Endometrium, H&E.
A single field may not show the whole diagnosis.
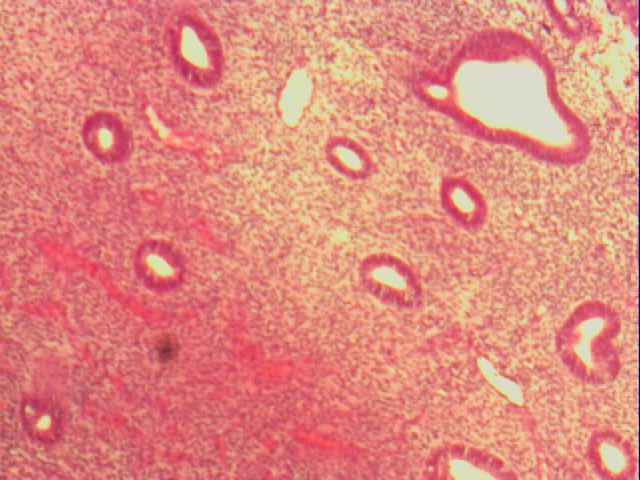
Diagnosis: normal endometrium, proliferative (follicular) phase.